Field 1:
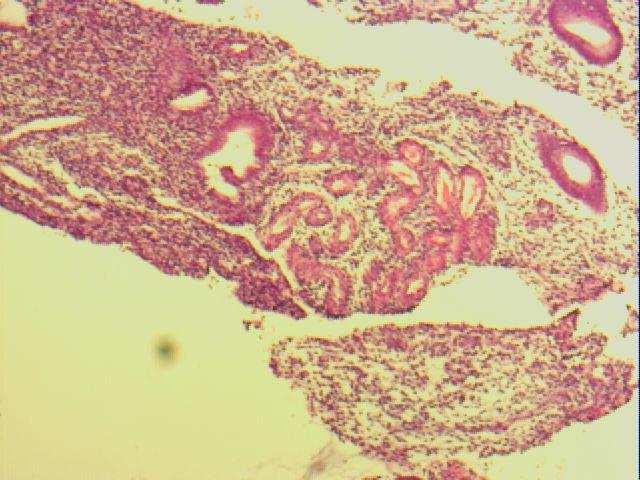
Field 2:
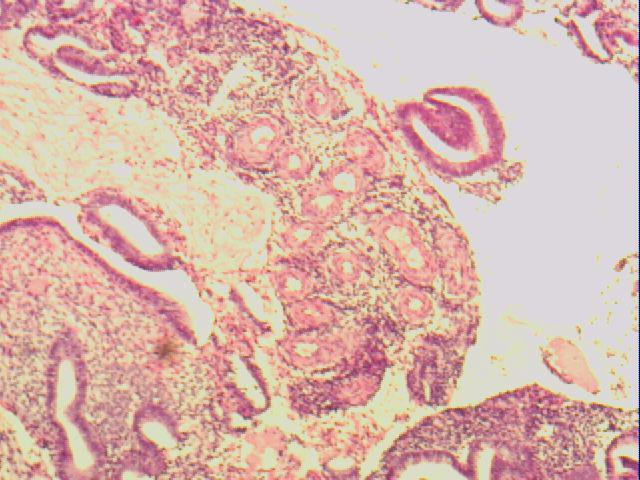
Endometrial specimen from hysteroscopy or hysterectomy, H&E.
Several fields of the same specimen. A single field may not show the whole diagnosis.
The tissue shows proliferative-phase endometrium.